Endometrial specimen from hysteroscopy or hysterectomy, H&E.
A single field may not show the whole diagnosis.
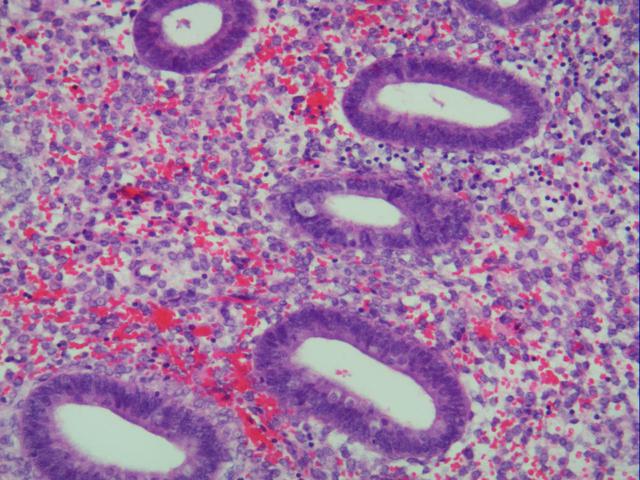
Appearances are of proliferative-phase endometrium.